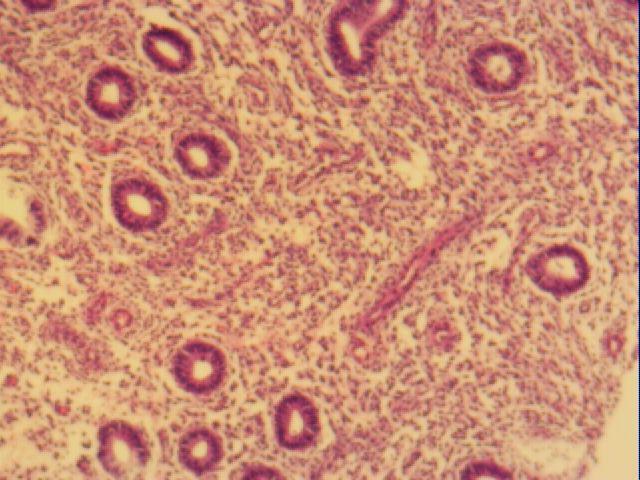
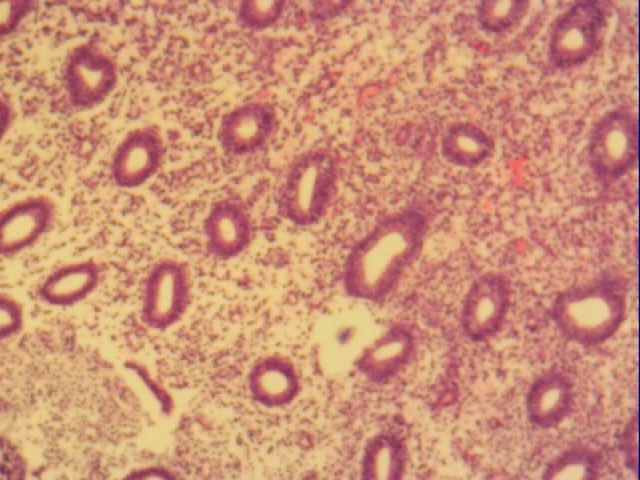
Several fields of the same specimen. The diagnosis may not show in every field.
Endometrium, H&E.
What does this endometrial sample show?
Proliferative-phase endometrium.